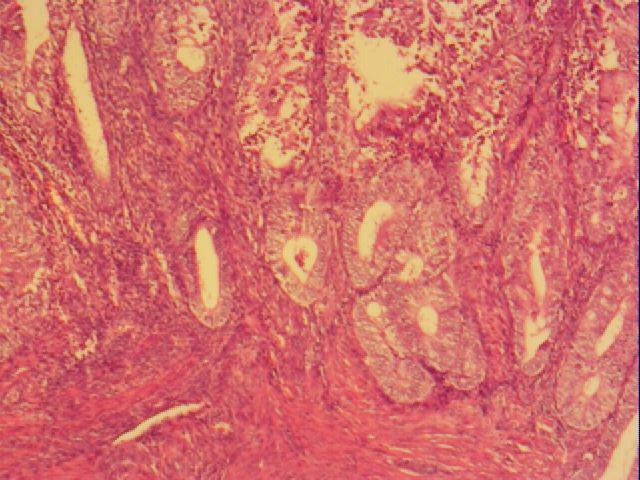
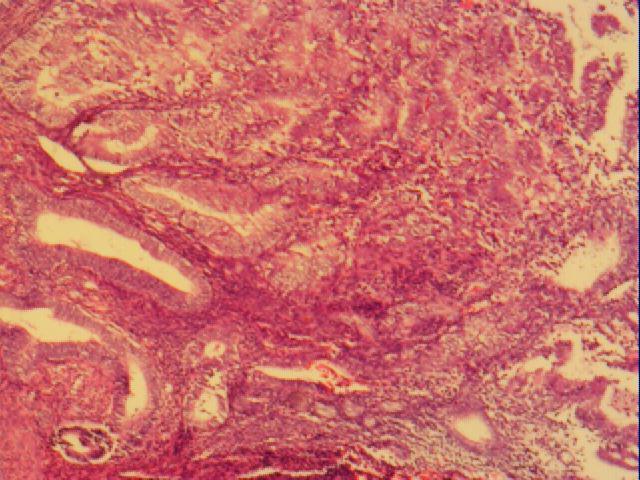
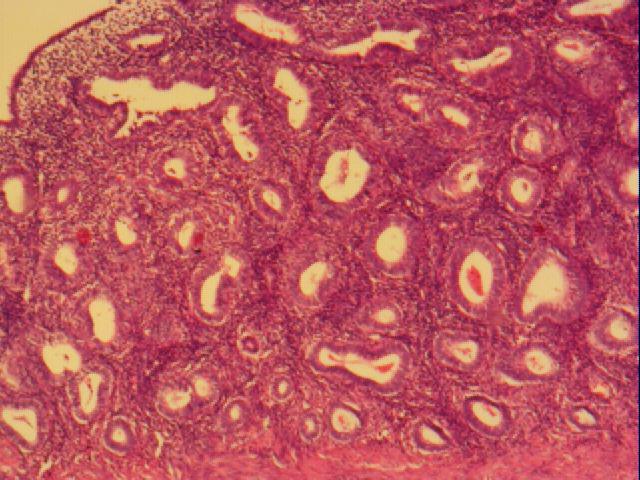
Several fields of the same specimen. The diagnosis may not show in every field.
Endometrial specimen from hysteroscopy or hysterectomy, H&E.
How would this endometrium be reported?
Endometrial adenocarcinoma.